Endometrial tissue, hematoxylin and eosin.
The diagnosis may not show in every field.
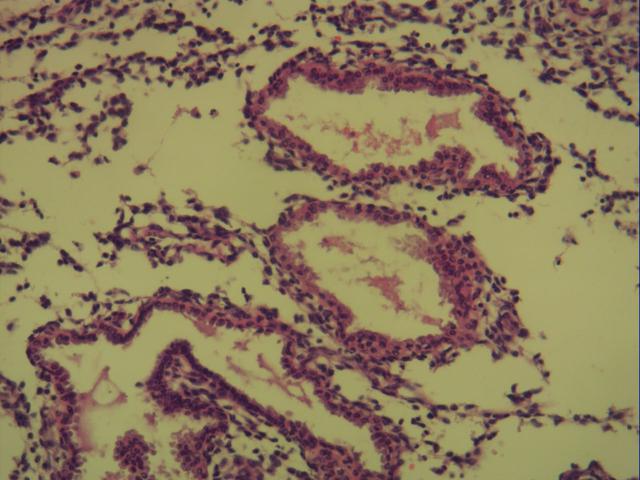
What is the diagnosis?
Secretory-phase endometrium.